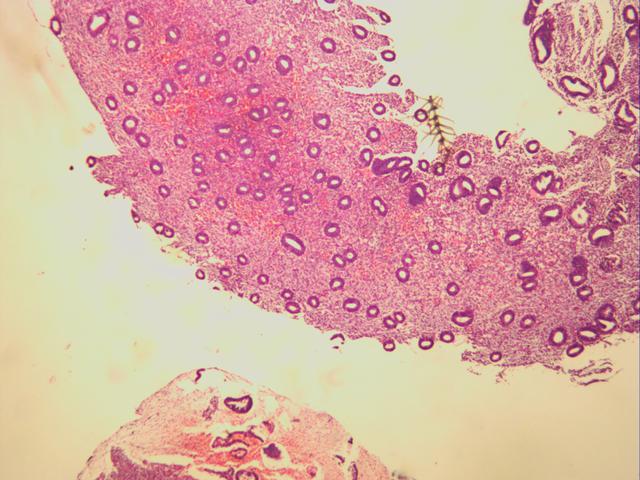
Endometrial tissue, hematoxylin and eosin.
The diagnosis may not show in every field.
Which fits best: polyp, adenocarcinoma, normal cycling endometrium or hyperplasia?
Normal cycling endometrium.
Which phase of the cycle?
Proliferative.